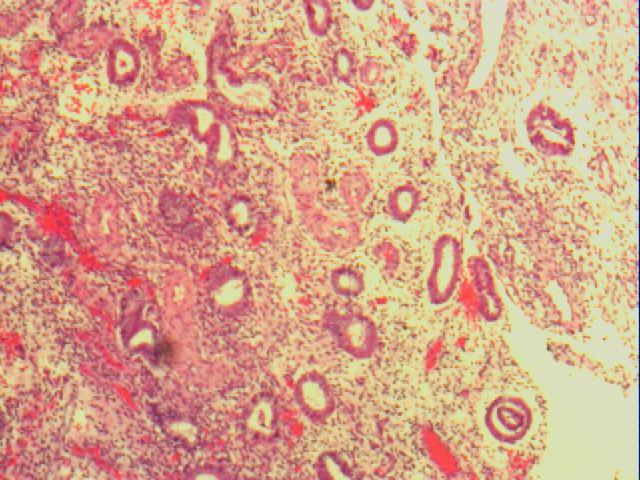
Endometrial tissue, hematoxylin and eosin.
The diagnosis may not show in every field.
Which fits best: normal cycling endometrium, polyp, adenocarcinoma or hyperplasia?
Polyp.